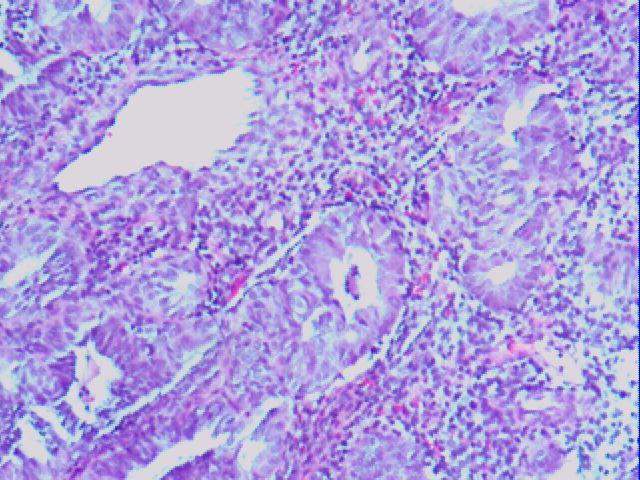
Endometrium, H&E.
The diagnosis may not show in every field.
Impression: complex endometrial hyperplasia.